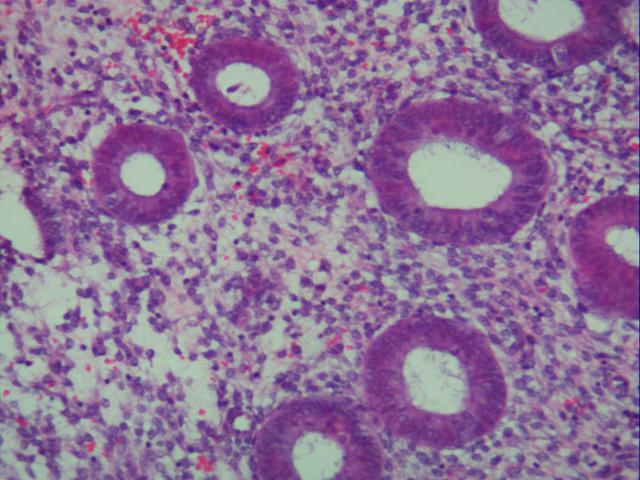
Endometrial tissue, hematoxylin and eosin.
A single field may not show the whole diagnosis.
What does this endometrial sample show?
Normal endometrium, proliferative (follicular) phase.